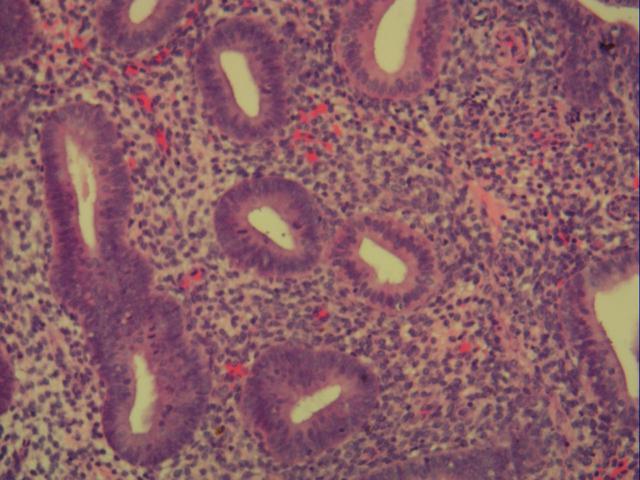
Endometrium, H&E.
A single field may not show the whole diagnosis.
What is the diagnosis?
Proliferative-phase endometrium.